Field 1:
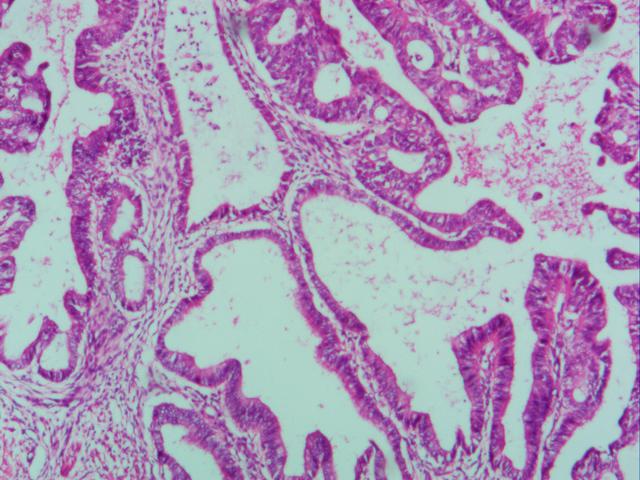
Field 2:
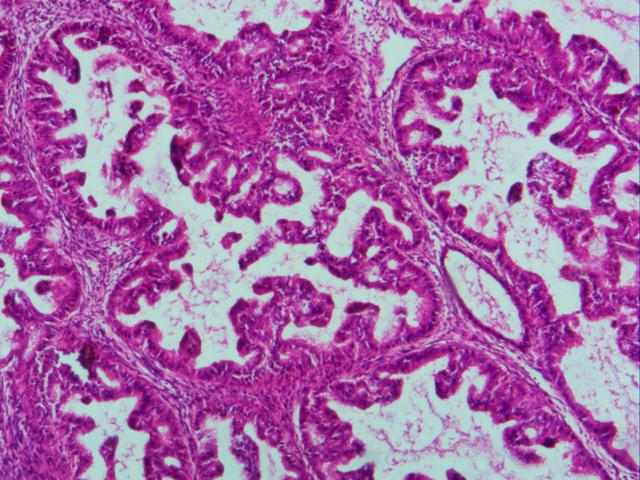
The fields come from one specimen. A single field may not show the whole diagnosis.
Endometrium, H&E.
Impression: adenocarcinoma of the endometrium.